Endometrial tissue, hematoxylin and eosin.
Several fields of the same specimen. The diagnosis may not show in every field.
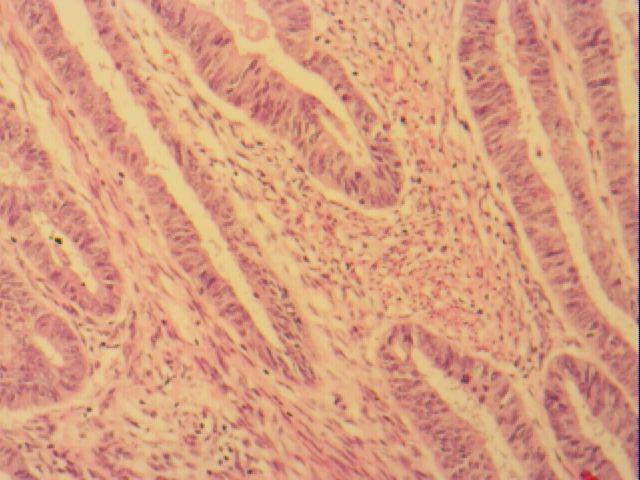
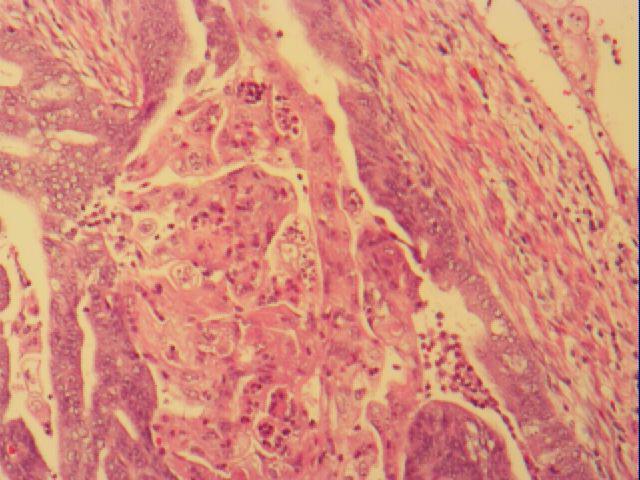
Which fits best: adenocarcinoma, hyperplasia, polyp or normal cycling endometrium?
Adenocarcinoma.